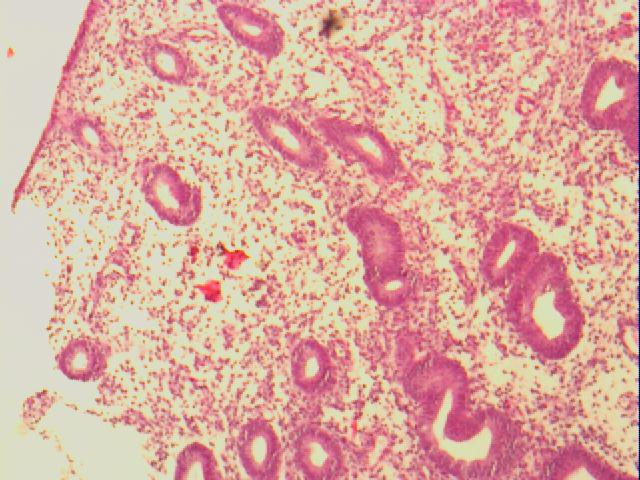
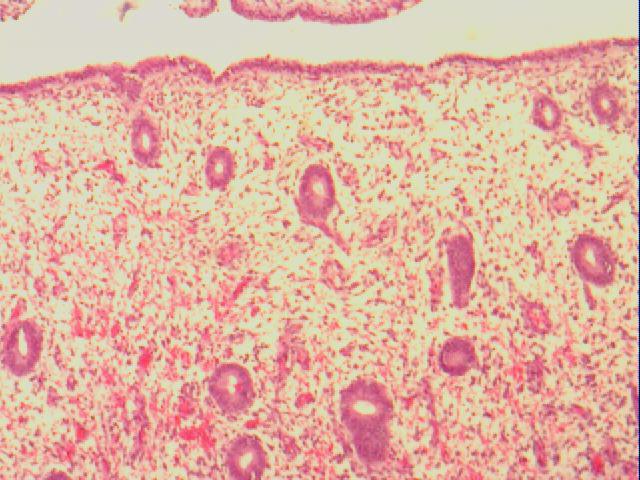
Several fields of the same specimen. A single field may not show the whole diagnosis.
Endometrial specimen from hysteroscopy or hysterectomy, H&E.
The tissue shows proliferative-phase endometrium.